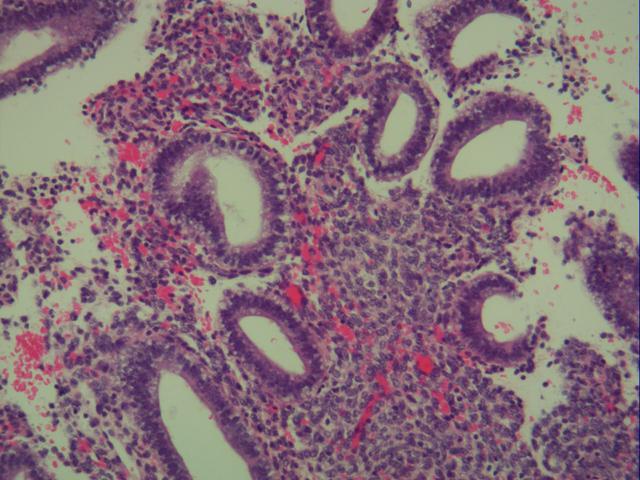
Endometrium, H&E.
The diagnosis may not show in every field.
Diagnosis: secretory-phase endometrium.